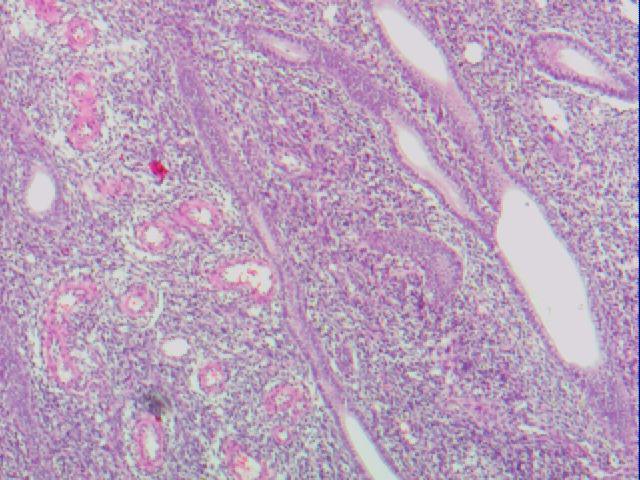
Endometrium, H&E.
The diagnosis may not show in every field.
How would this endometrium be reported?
Endometrial polyp.